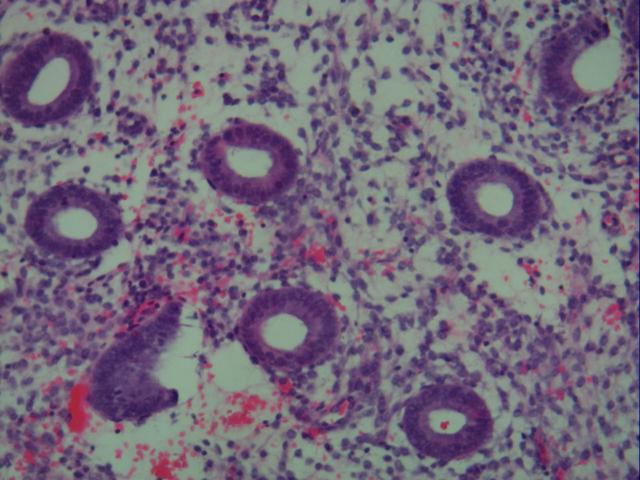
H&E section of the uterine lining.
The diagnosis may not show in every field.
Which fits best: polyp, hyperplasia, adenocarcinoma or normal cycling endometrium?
Normal cycling endometrium.
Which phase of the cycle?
Proliferative.